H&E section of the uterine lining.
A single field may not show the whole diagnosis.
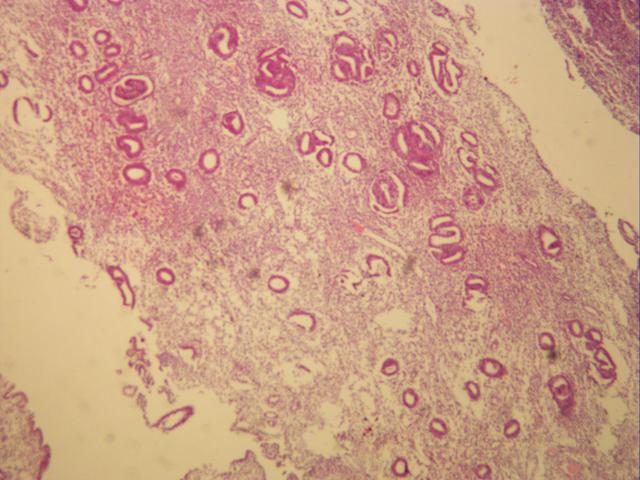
Appearances are of normal endometrium, proliferative (follicular) phase.